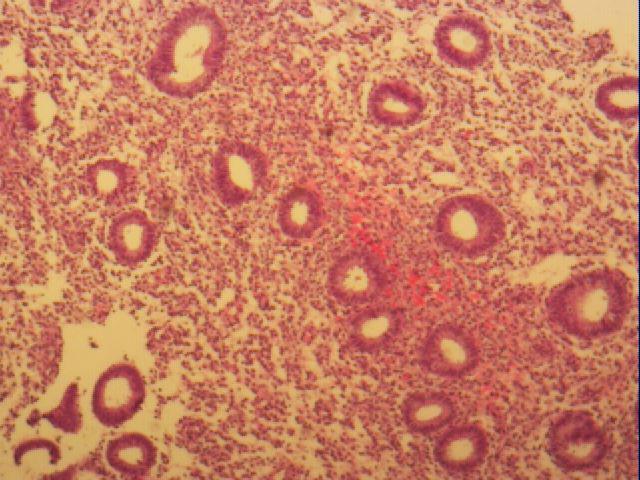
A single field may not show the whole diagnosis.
Endometrium, H&E.
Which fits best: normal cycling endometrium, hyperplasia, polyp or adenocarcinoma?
Normal cycling endometrium.
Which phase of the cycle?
Proliferative.